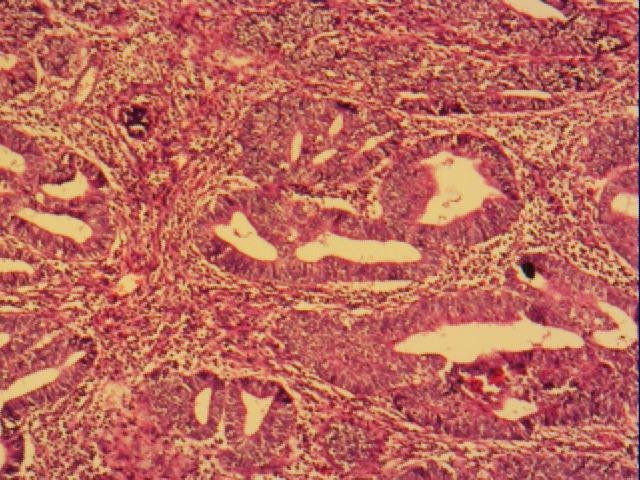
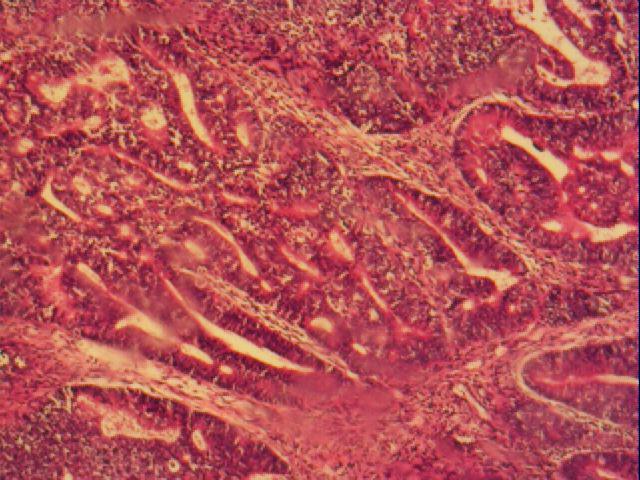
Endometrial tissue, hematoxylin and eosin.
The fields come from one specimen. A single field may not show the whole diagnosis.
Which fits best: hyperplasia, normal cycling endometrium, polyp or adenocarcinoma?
Adenocarcinoma.